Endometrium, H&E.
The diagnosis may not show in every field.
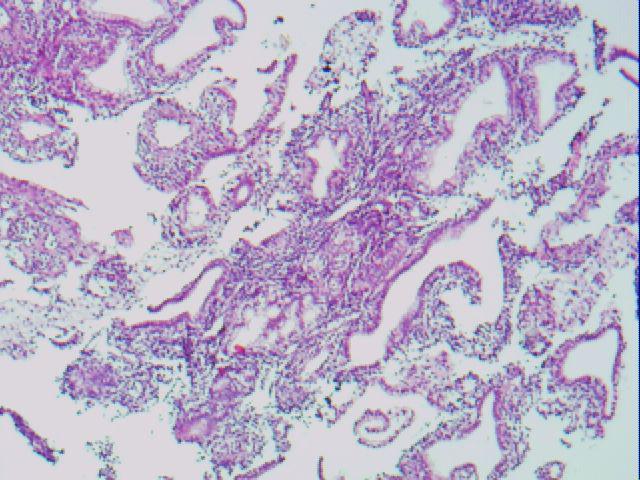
Appearances are of normal secretory endometrium.